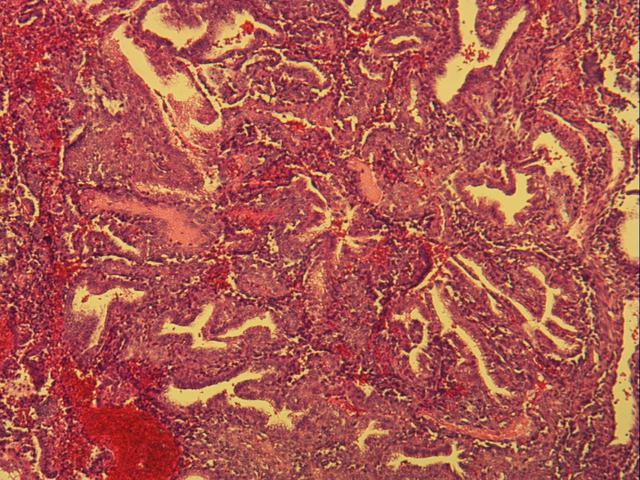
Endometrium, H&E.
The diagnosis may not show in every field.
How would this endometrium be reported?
Secretory-phase endometrium.